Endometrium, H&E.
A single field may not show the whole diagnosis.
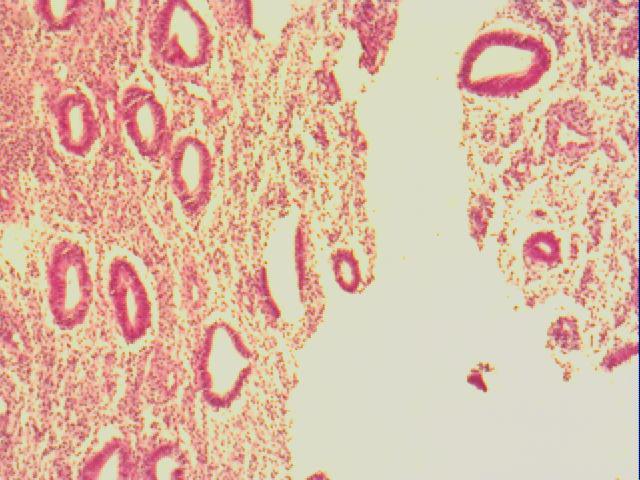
The findings are those of normal proliferative endometrium.